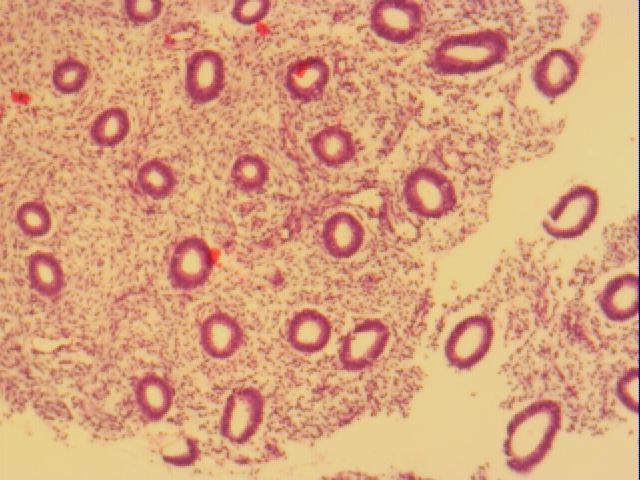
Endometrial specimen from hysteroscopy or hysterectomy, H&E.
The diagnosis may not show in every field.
The findings are those of normal proliferative endometrium.